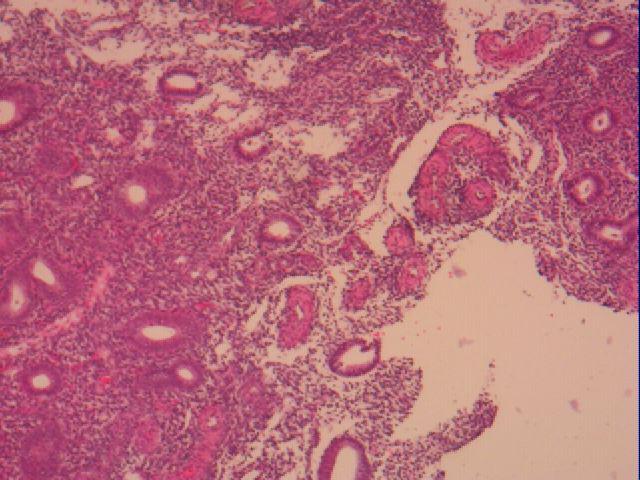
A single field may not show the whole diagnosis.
Endometrium, H&E.
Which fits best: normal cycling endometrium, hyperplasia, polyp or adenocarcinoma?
Polyp.